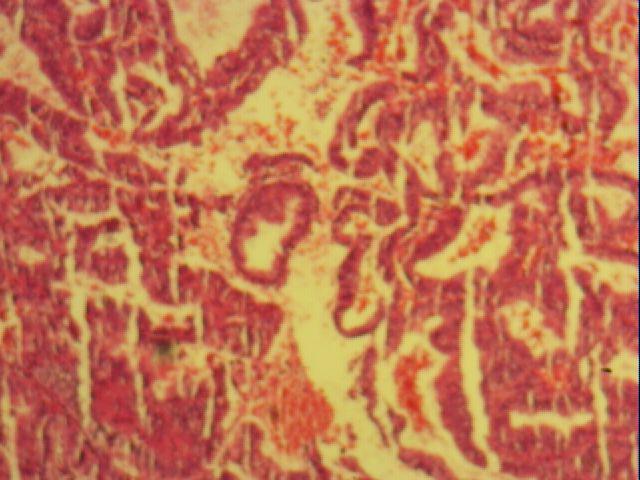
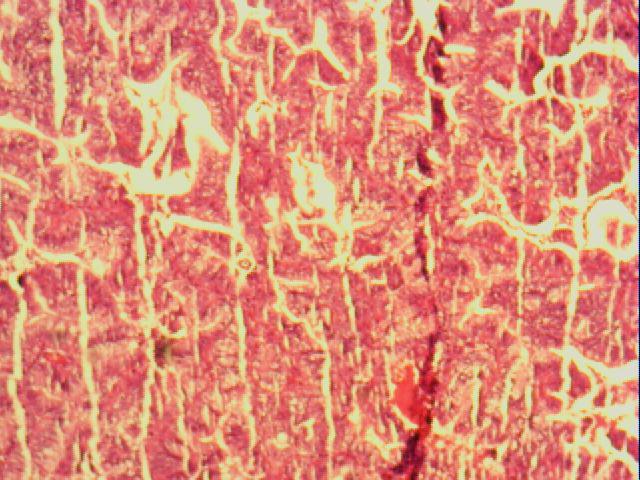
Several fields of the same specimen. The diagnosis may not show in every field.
H&E section of the uterine lining.
Impression: endometrial adenocarcinoma.